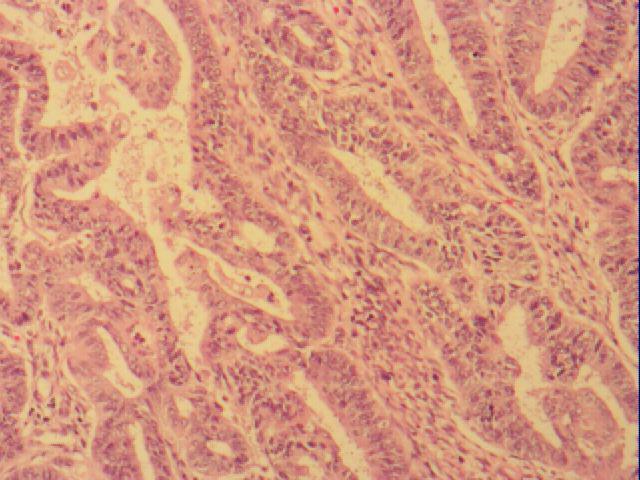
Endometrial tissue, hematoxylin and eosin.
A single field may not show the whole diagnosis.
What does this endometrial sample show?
Endometrial adenocarcinoma.